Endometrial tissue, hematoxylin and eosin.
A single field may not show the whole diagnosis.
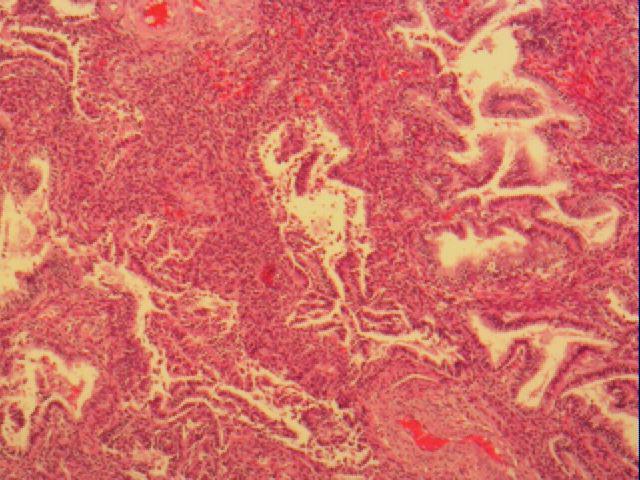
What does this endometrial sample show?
Normal endometrium, secretory (luteal) phase.